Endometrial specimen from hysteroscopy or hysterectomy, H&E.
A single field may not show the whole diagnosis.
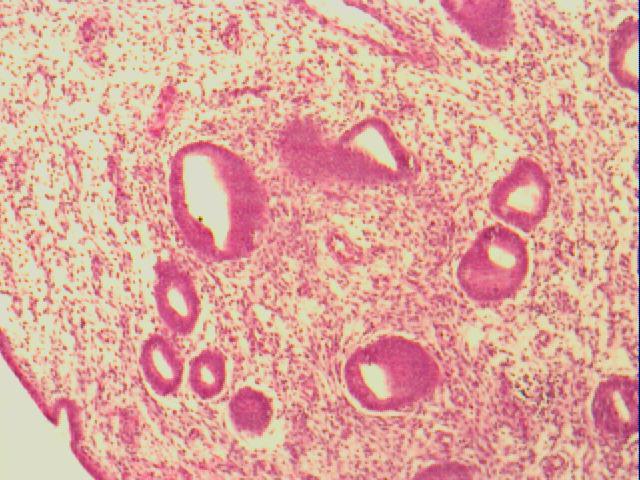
Impression: normal endometrium, proliferative (follicular) phase.